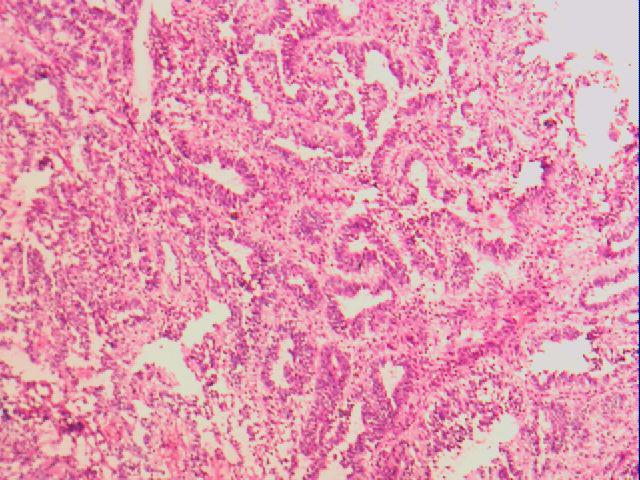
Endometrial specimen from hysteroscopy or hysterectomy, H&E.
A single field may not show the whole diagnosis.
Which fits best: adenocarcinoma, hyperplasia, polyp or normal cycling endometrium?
Adenocarcinoma.